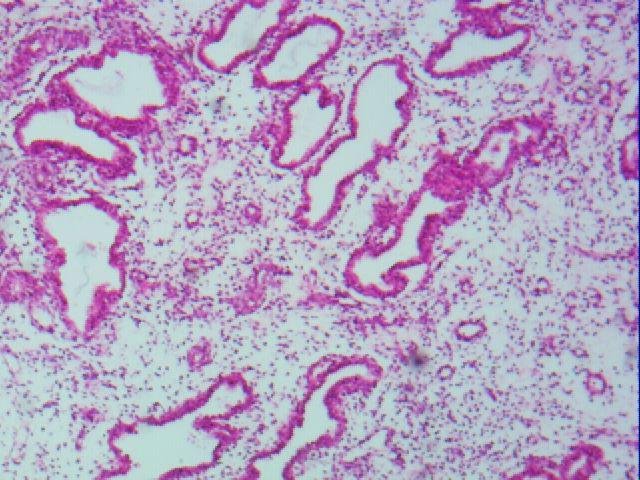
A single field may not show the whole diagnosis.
Endometrial tissue, hematoxylin and eosin.
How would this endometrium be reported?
Normal endometrium, secretory (luteal) phase.